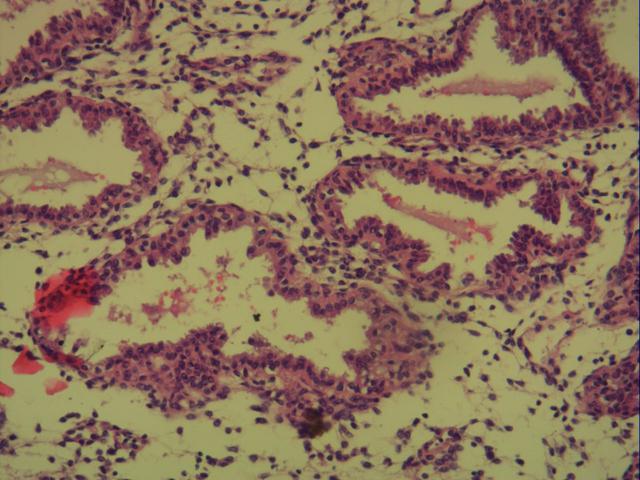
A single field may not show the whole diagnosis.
Endometrium, H&E.
Impression: normal secretory endometrium.